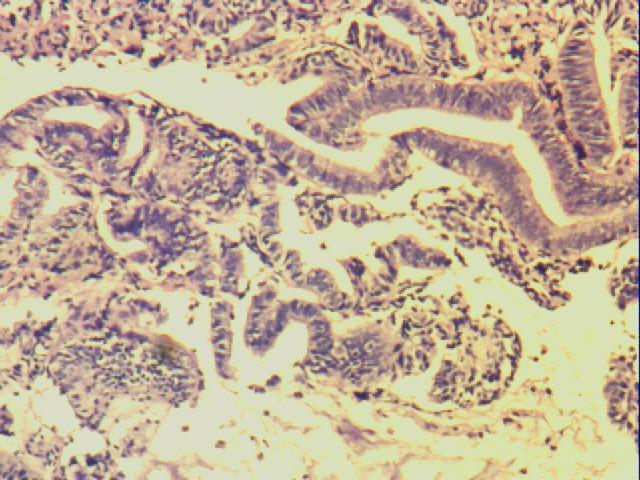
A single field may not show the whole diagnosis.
Endometrium, H&E.
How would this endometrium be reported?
Endometrial hyperplasia, complex pattern.